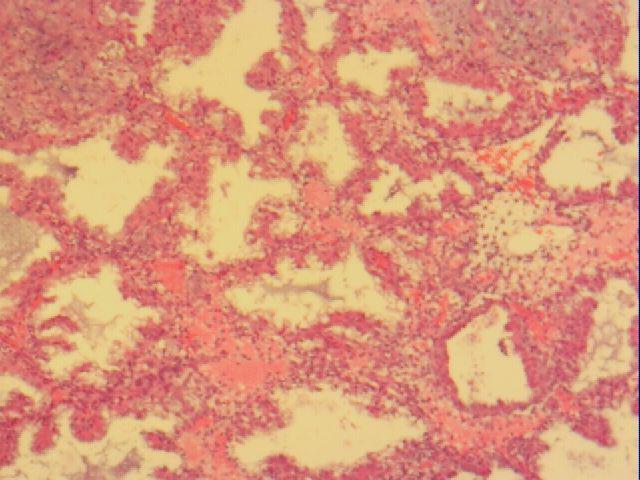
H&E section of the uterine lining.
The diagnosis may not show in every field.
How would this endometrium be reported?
Normal secretory endometrium.